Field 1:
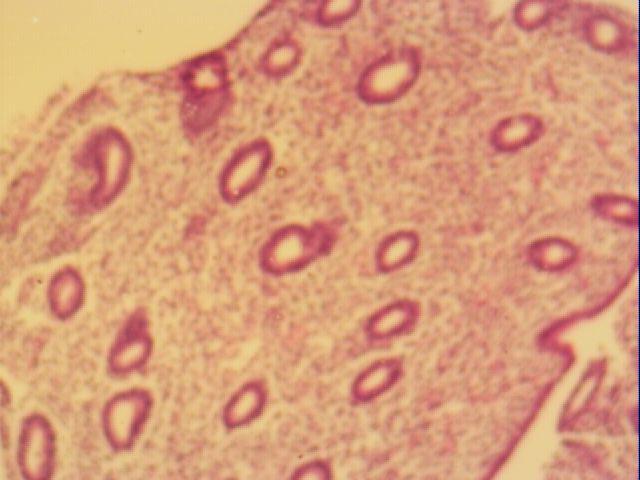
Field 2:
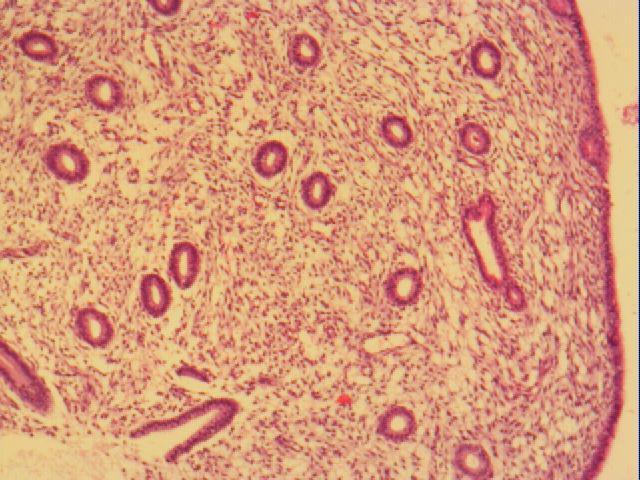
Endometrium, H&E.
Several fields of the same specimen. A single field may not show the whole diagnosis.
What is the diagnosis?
Proliferative-phase endometrium.